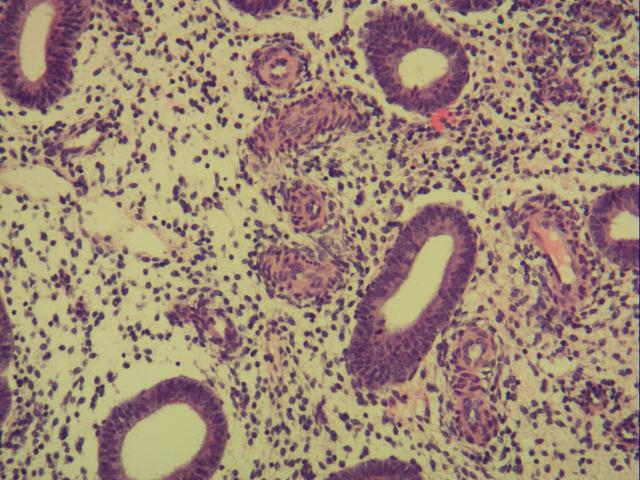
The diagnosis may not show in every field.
Endometrial specimen from hysteroscopy or hysterectomy, H&E.
Impression: normal endometrium, proliferative (follicular) phase.